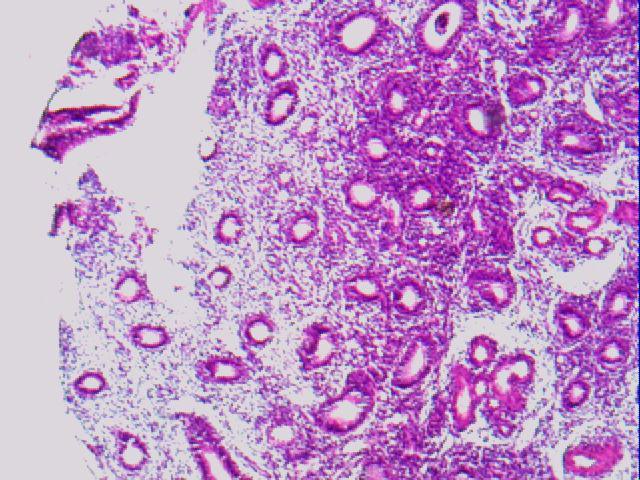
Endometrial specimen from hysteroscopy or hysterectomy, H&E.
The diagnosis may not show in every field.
Appearances are of normal proliferative endometrium.